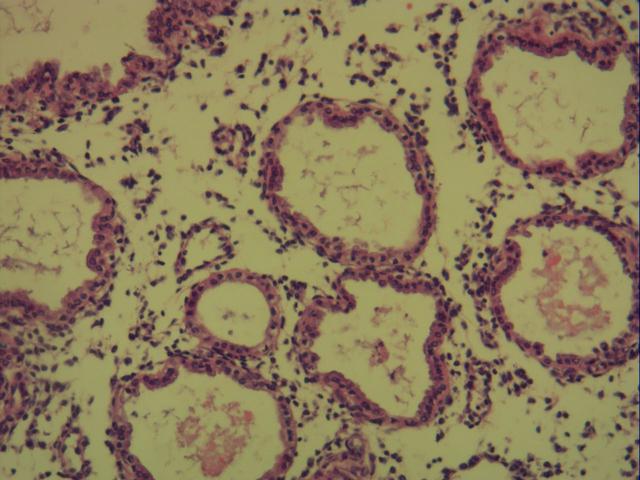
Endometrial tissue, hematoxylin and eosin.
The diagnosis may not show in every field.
Diagnosis: secretory-phase endometrium.